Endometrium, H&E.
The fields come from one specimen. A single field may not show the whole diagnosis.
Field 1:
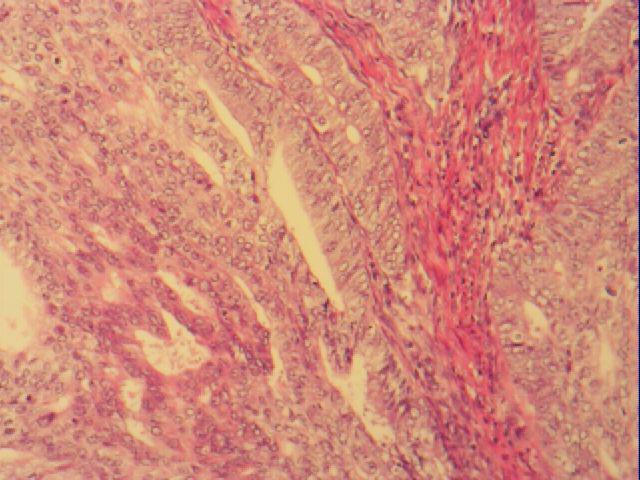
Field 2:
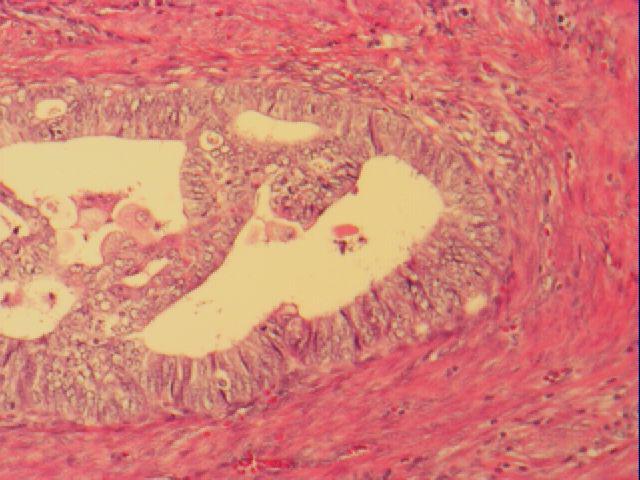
The findings are those of endometrial adenocarcinoma.